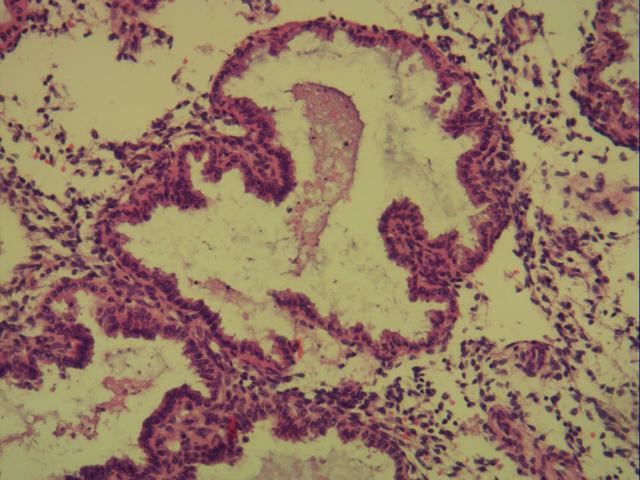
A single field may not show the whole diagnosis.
Endometrial tissue, hematoxylin and eosin.
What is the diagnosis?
Normal secretory endometrium.